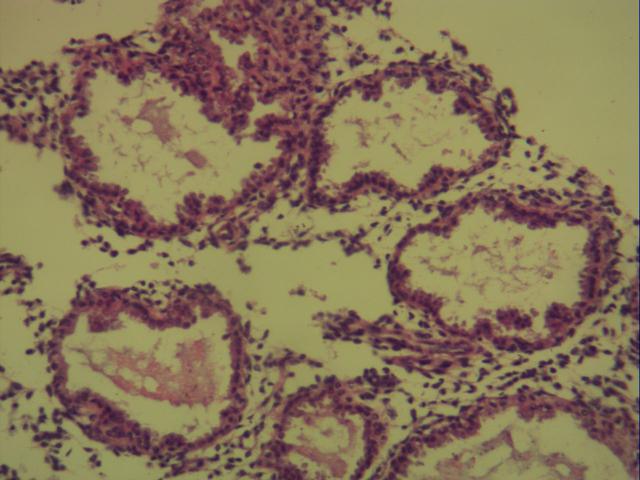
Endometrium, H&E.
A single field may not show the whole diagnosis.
Appearances are of normal endometrium, secretory (luteal) phase.